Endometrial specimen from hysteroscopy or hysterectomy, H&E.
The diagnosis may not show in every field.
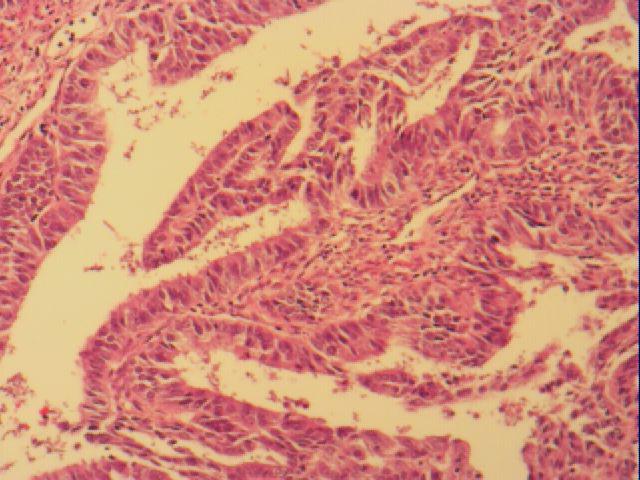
Impression: endometrial adenocarcinoma.